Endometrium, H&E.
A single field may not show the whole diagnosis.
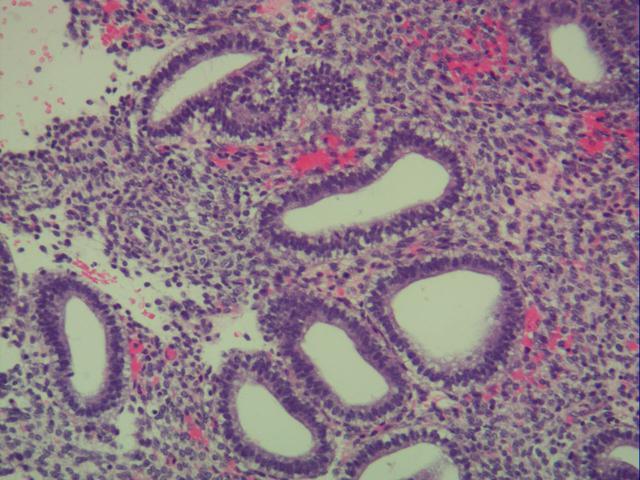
Impression: secretory-phase endometrium.